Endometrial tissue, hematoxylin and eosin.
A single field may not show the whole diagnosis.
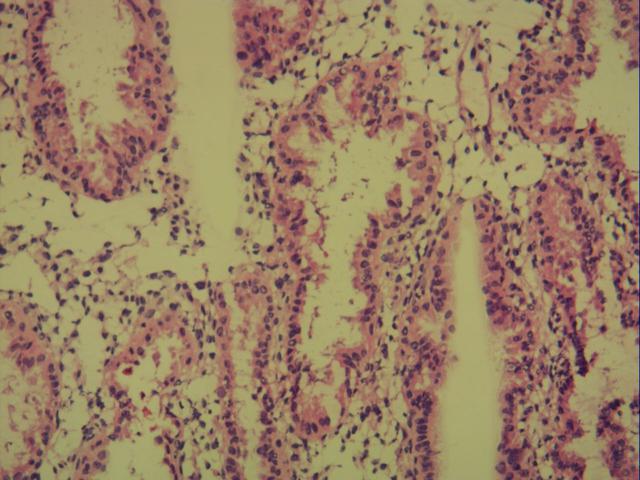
Impression: secretory-phase endometrium.